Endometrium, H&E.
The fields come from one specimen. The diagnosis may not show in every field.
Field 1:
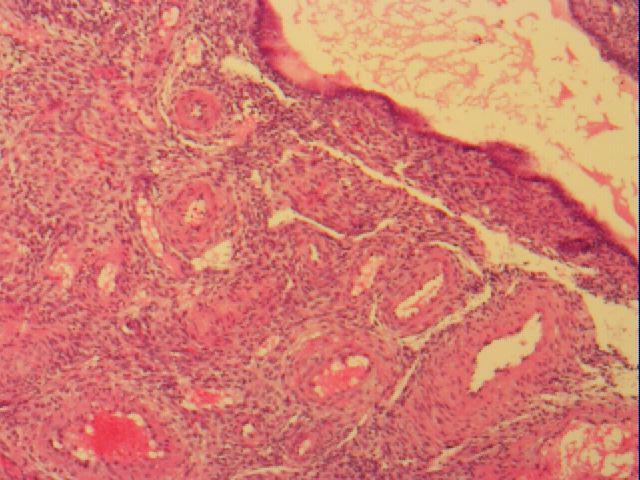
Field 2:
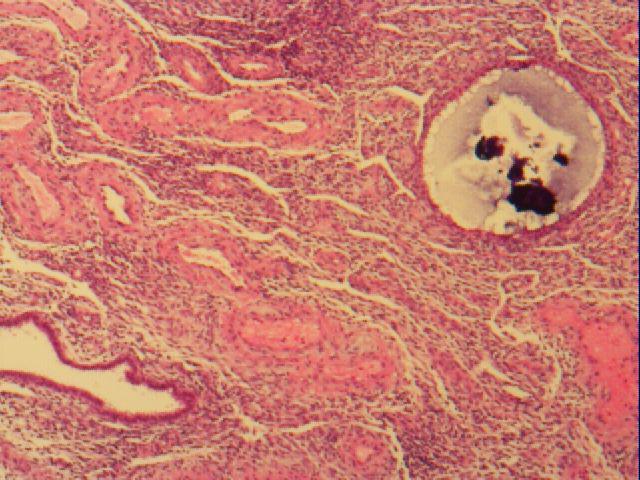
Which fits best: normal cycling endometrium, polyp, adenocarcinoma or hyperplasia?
Polyp.